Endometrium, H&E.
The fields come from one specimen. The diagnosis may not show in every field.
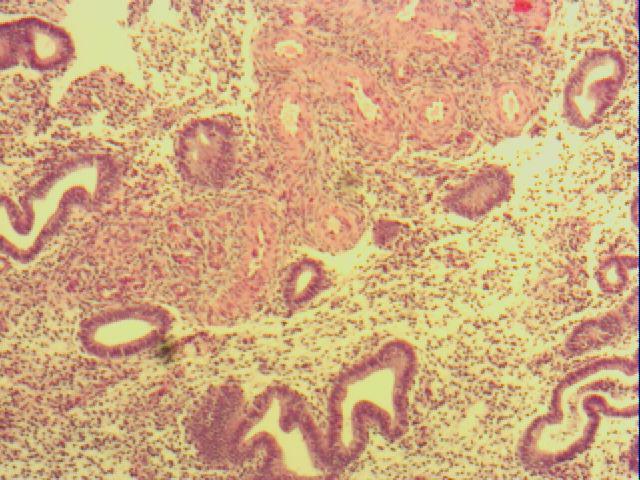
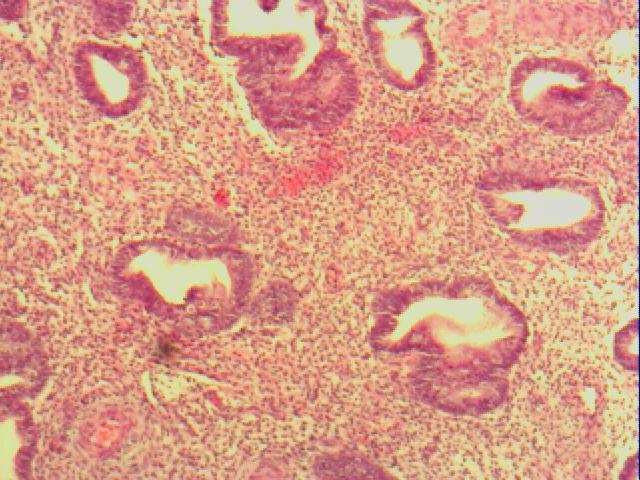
Impression: endometrial polyp.